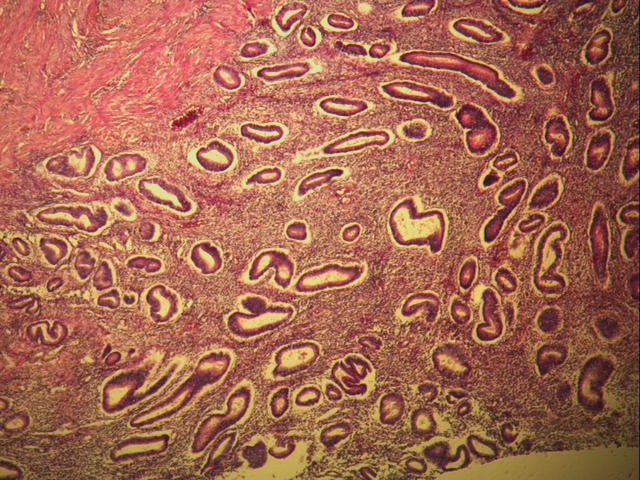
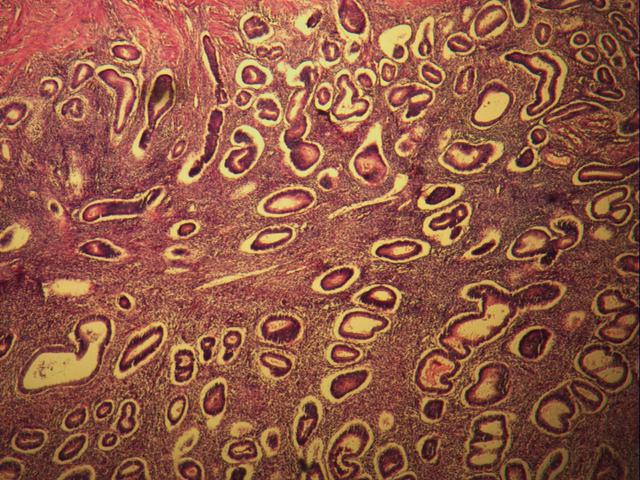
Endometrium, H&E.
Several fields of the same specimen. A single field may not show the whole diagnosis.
The tissue shows normal endometrium, proliferative (follicular) phase.